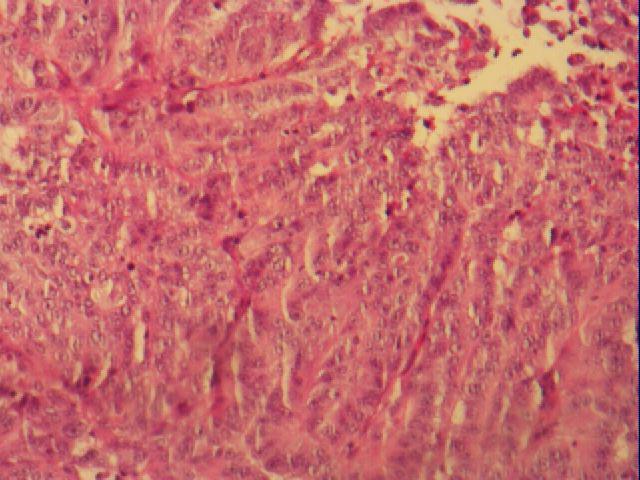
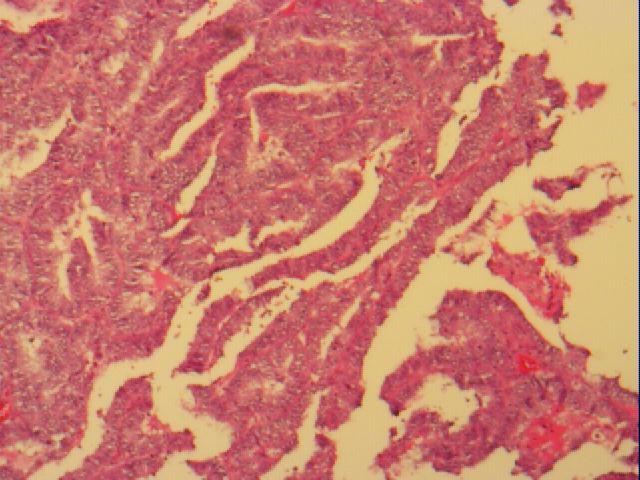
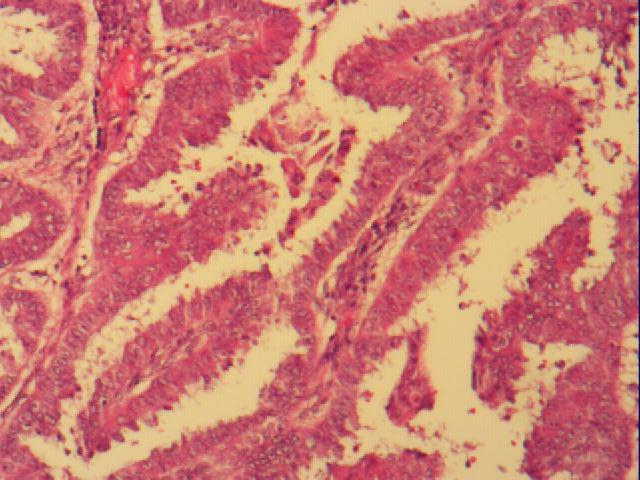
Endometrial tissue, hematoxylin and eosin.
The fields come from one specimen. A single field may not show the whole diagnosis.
Diagnosis: endometrial adenocarcinoma.